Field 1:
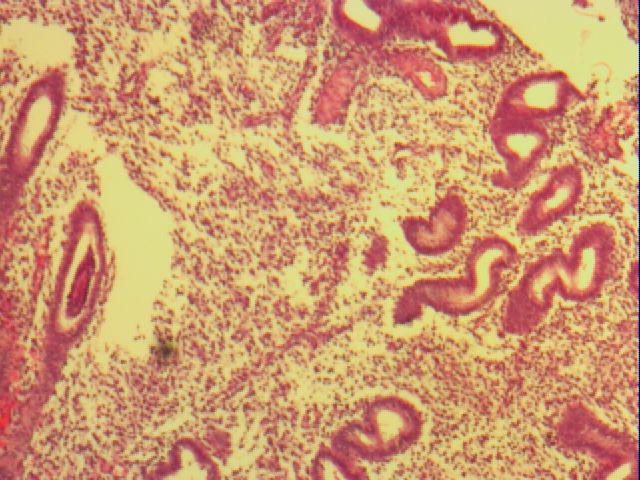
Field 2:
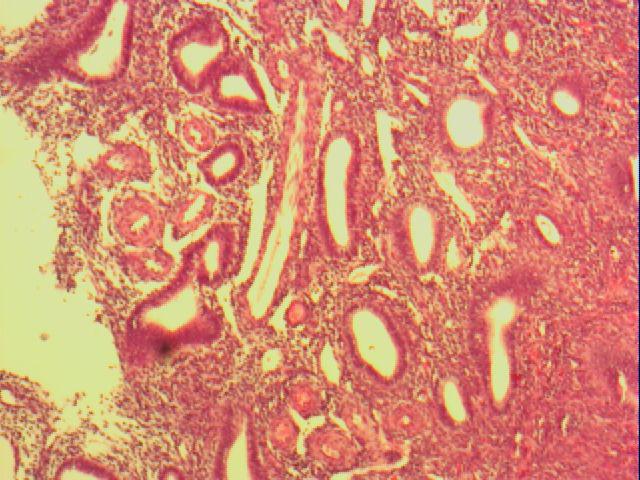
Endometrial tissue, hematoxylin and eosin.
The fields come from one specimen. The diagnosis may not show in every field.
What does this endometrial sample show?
Endometrial polyp.